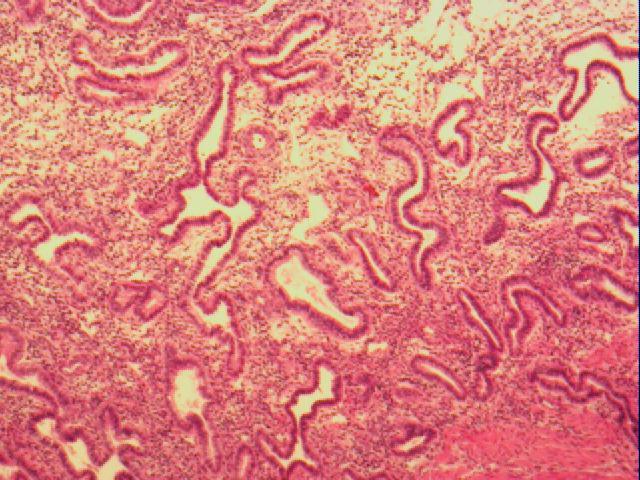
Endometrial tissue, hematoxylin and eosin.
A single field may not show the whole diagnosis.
Diagnosis: normal endometrium, secretory (luteal) phase.